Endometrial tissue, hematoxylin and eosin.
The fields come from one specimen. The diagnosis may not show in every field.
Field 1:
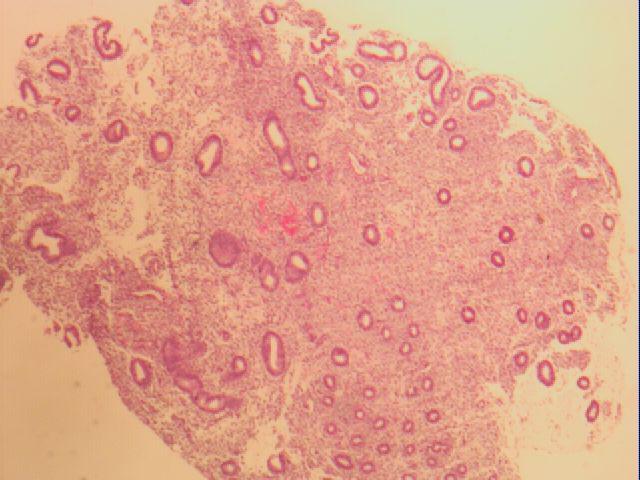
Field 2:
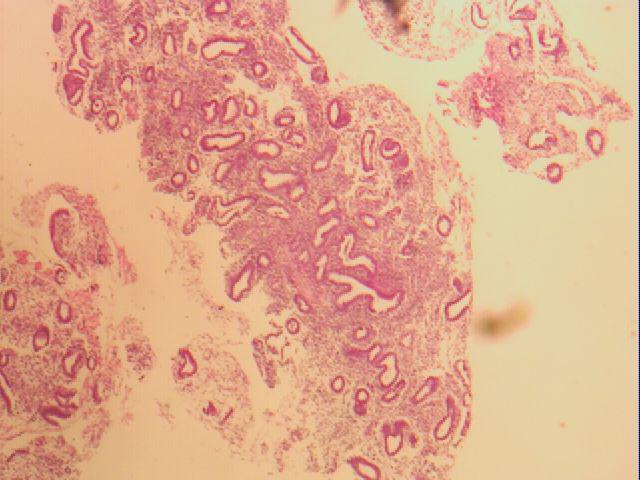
Appearances are of normal proliferative endometrium.